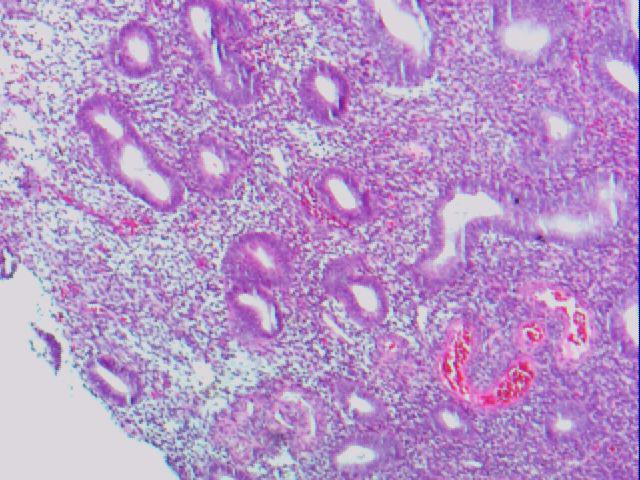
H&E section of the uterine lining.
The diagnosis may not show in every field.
Impression: endometrial polyp.